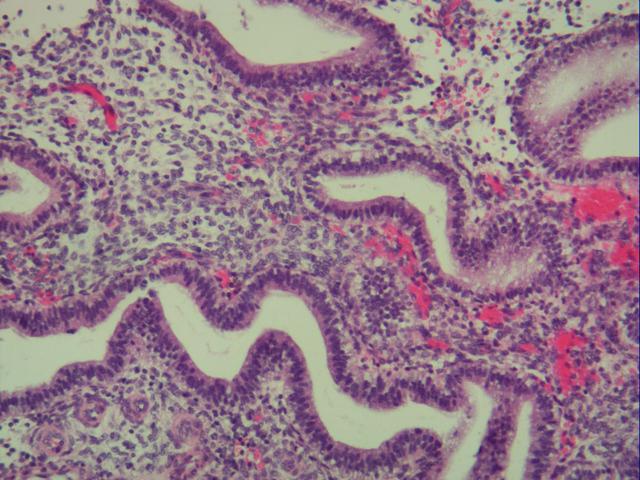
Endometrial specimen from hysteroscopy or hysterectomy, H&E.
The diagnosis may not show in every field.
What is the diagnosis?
Normal endometrium, secretory (luteal) phase.